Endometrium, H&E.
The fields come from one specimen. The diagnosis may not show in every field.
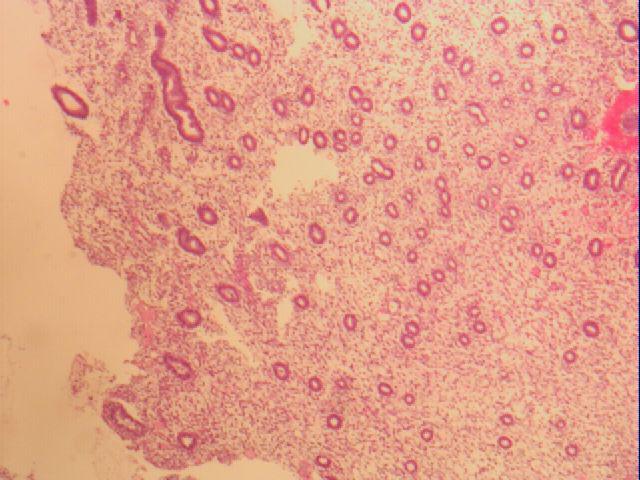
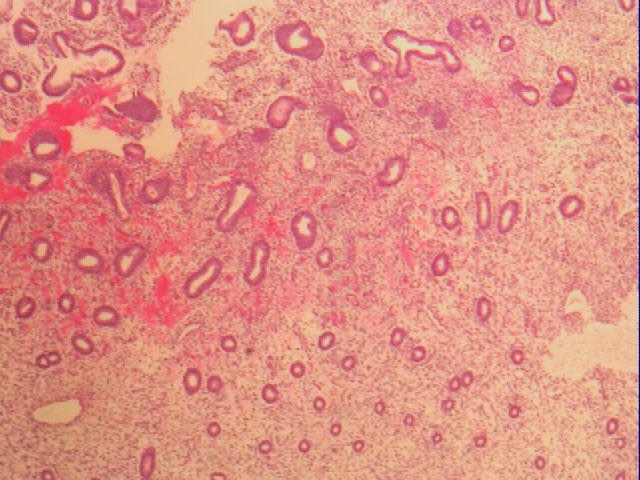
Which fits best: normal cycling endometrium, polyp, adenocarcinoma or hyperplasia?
Normal cycling endometrium.
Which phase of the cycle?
Proliferative.